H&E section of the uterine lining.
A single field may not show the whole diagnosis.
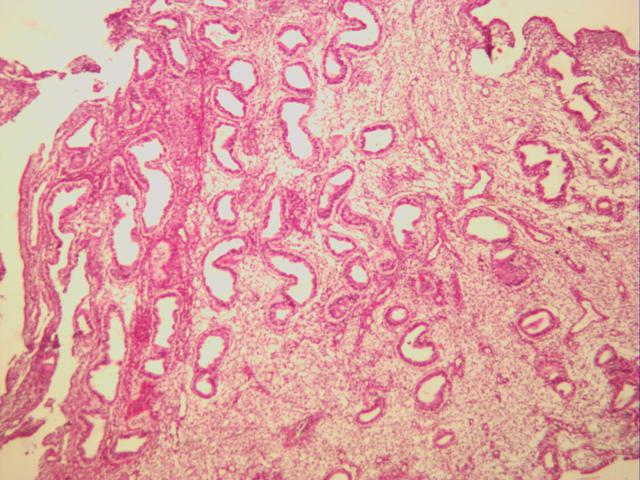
Impression: normal proliferative endometrium.